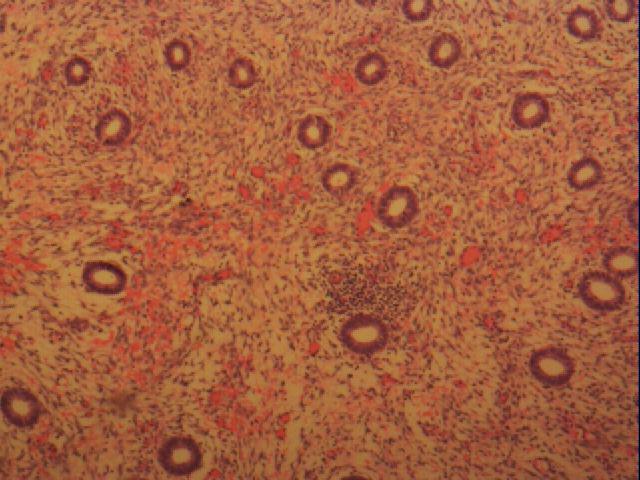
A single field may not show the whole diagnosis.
H&E section of the uterine lining.
Impression: normal proliferative endometrium.